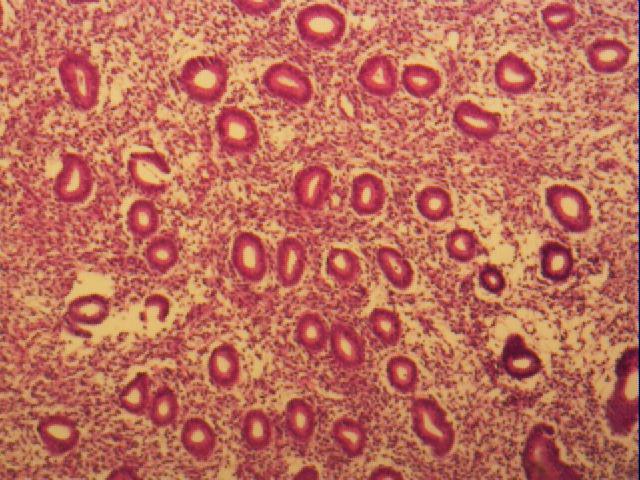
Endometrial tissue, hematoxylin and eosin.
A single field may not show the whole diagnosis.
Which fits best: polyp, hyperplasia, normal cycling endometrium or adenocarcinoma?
Normal cycling endometrium.
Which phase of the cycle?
Proliferative.